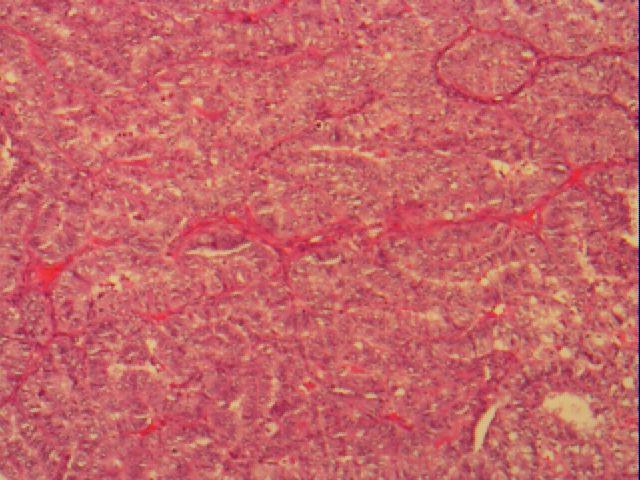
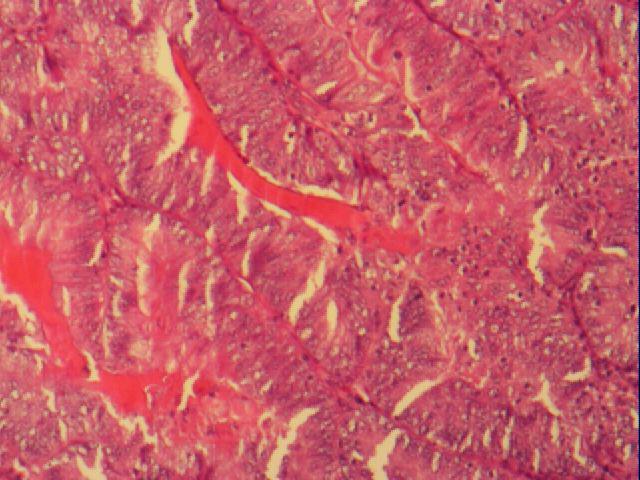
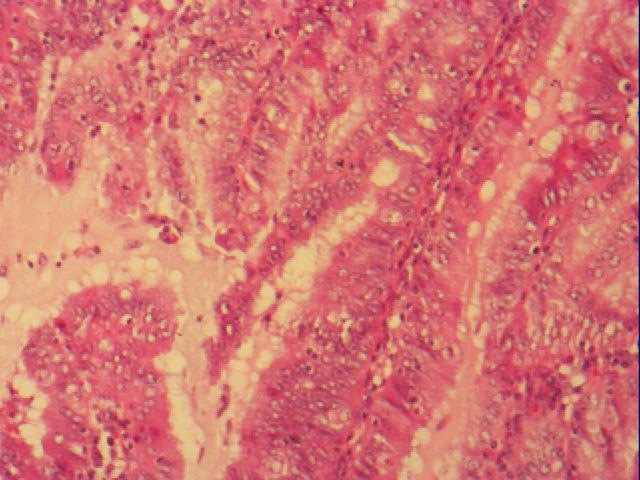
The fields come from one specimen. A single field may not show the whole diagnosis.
Endometrium, H&E.
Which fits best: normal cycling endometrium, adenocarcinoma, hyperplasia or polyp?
Adenocarcinoma.